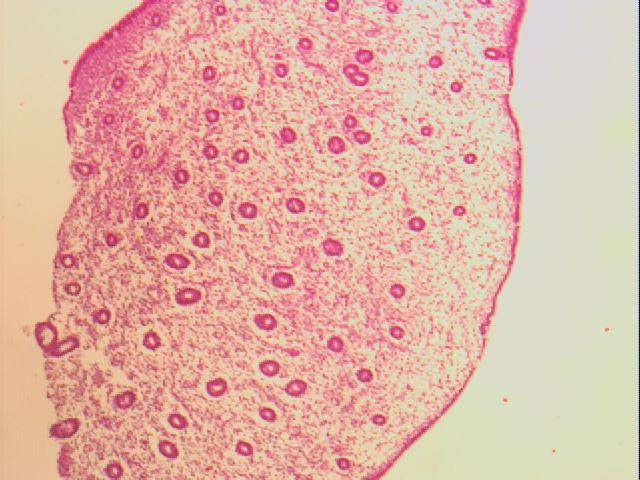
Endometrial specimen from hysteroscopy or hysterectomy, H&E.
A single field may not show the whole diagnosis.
Appearances are of proliferative-phase endometrium.